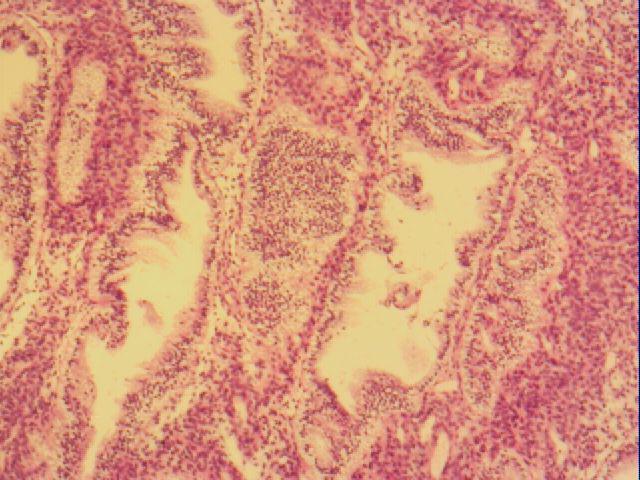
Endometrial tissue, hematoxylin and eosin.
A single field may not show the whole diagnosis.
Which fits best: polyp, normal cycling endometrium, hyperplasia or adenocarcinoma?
Normal cycling endometrium.
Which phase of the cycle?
Secretory.